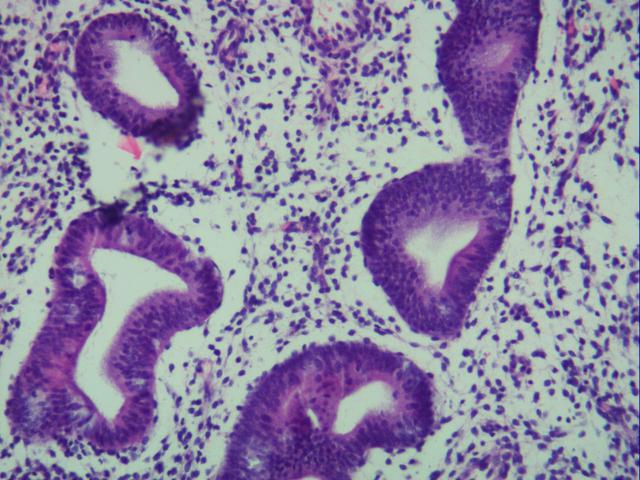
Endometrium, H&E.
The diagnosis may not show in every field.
Appearances are of normal proliferative endometrium.